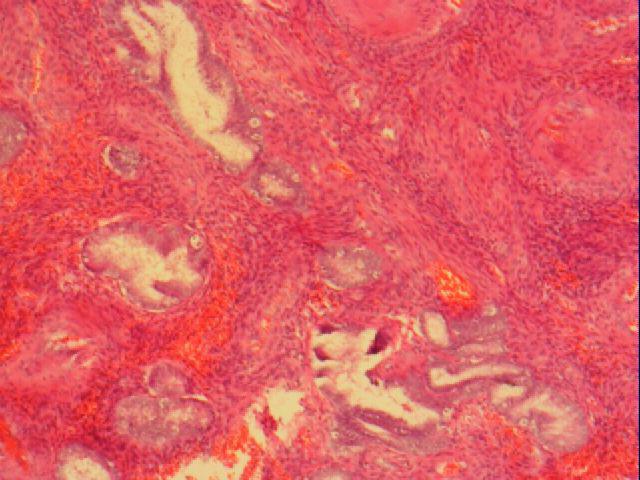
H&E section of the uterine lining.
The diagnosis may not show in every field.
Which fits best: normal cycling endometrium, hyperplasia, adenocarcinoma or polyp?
Polyp.